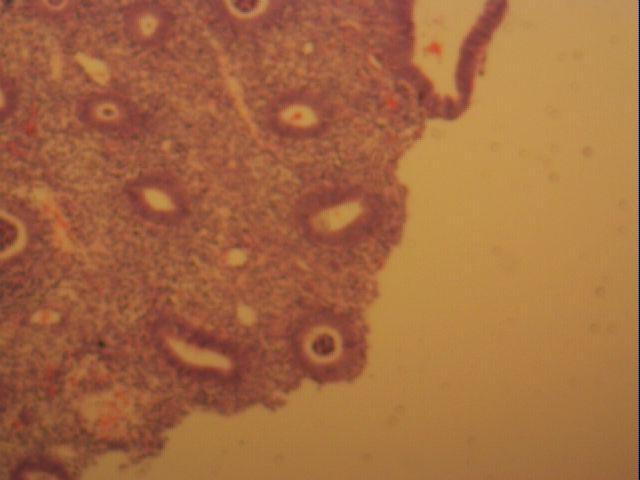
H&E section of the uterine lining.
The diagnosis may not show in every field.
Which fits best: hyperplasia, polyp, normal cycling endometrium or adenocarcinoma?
Normal cycling endometrium.
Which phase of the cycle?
Proliferative.